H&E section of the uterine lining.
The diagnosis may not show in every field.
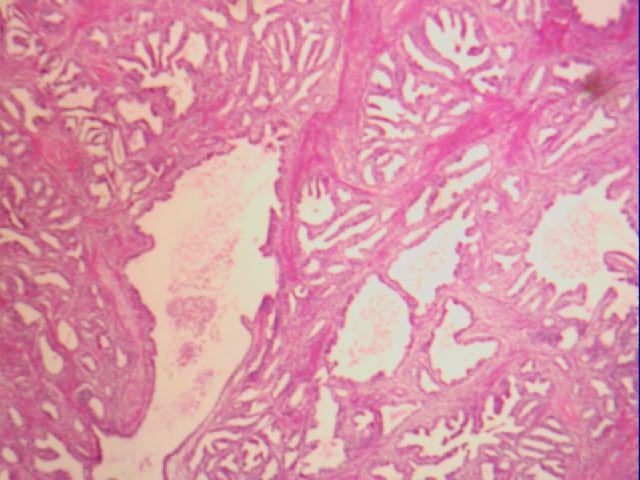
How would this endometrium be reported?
Adenocarcinoma of the endometrium.